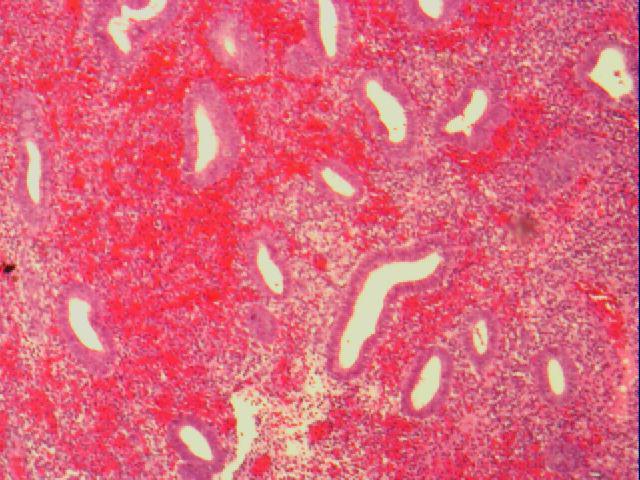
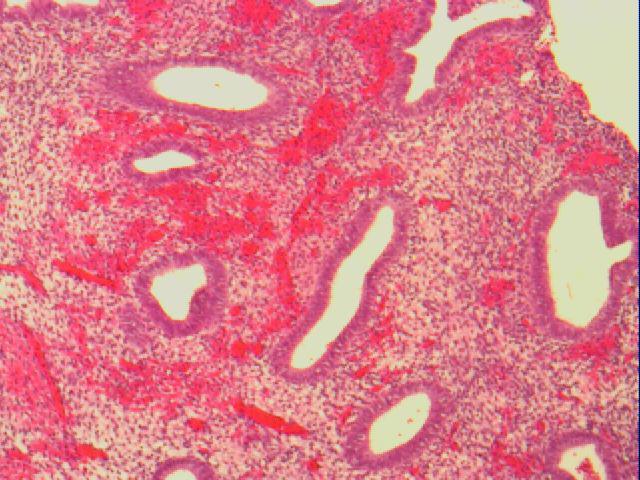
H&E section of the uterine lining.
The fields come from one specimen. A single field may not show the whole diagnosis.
Impression: normal endometrium, proliferative (follicular) phase.